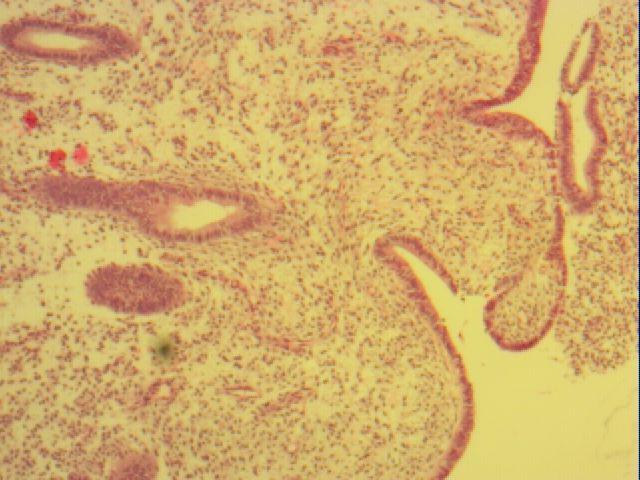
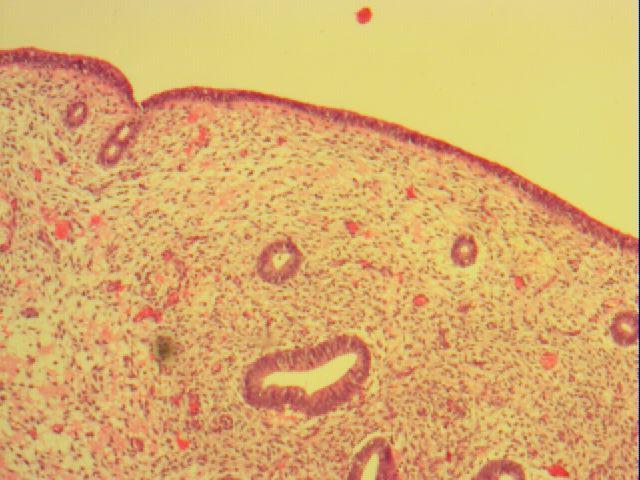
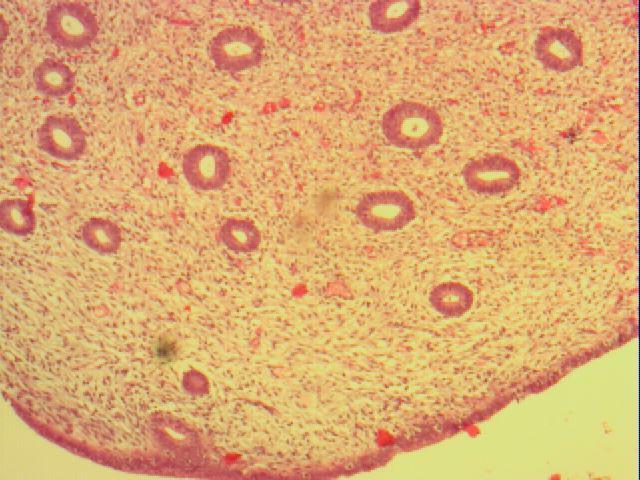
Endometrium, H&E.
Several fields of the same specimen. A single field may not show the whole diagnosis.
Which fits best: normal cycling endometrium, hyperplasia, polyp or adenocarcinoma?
Polyp.